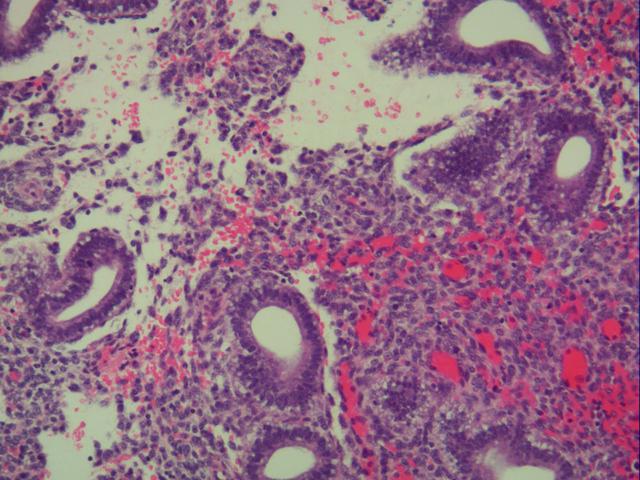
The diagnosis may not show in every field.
Endometrial specimen from hysteroscopy or hysterectomy, H&E.
Appearances are of normal endometrium, secretory (luteal) phase.